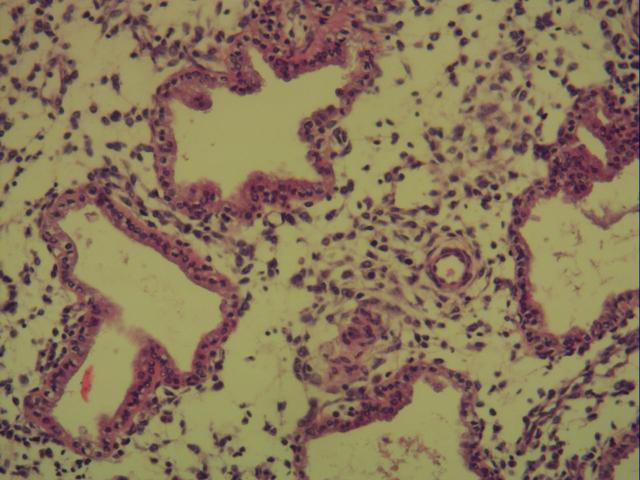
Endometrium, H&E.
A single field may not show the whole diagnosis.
Appearances are of normal endometrium, secretory (luteal) phase.